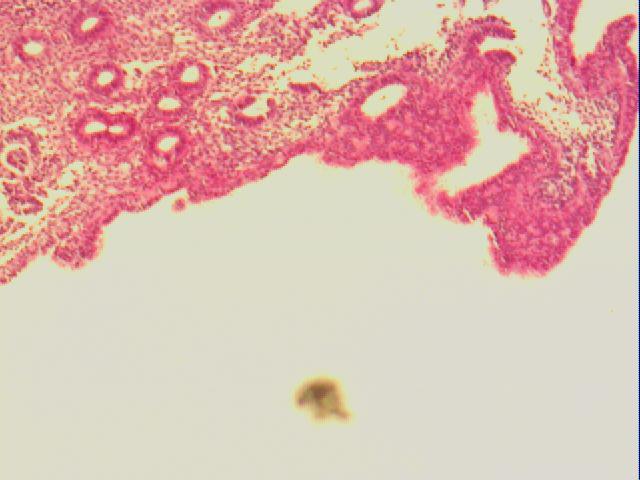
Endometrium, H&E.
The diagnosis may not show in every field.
Diagnosis: normal endometrium, proliferative (follicular) phase.